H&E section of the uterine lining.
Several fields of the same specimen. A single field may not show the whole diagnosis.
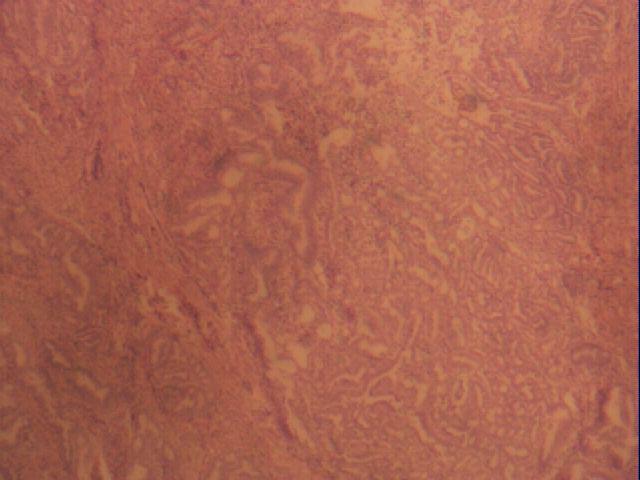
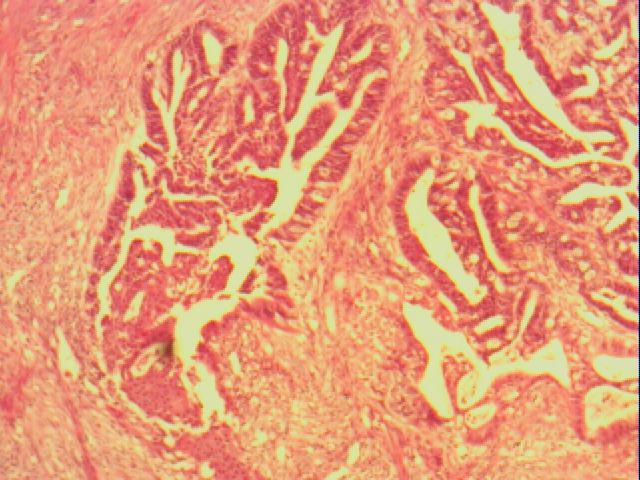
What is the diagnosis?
Endometrial adenocarcinoma.